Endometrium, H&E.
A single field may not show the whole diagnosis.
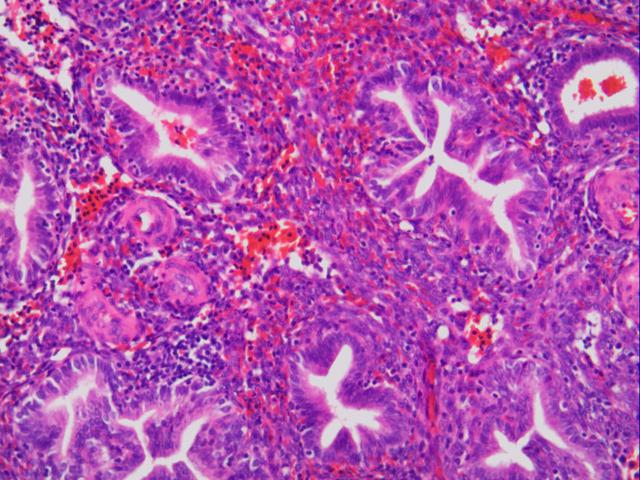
The tissue shows an endometrial polyp.